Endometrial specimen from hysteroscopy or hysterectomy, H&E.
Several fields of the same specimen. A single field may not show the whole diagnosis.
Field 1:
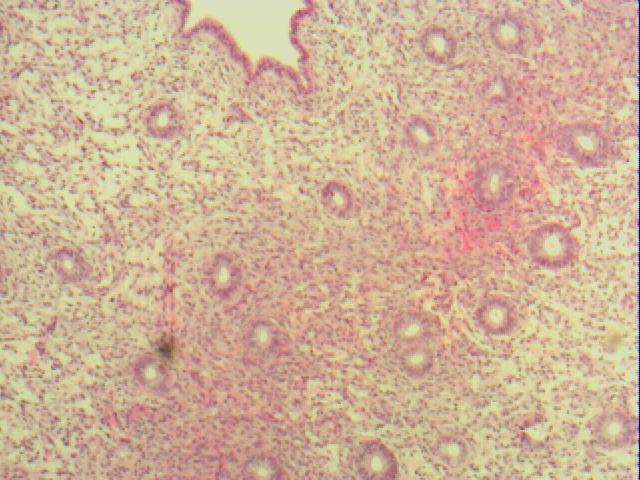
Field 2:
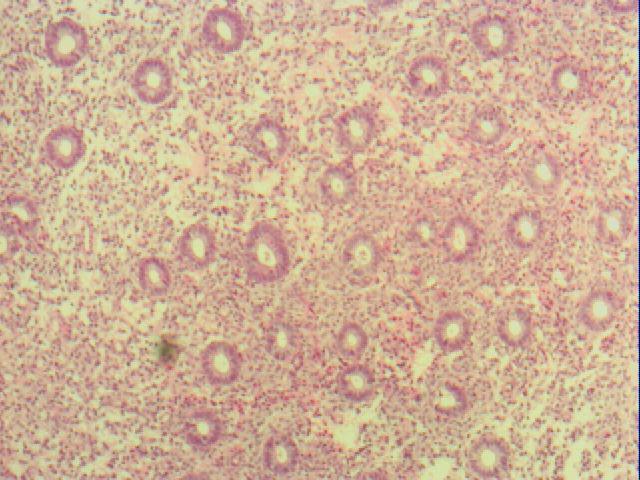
The tissue shows normal endometrium, proliferative (follicular) phase.